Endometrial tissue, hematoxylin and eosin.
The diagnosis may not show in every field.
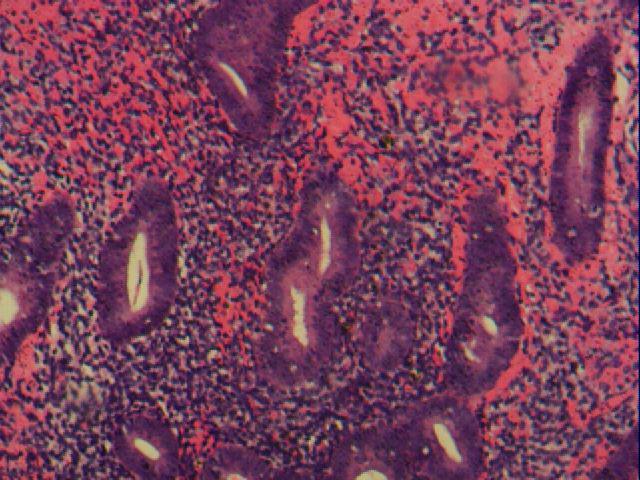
Impression: proliferative-phase endometrium.